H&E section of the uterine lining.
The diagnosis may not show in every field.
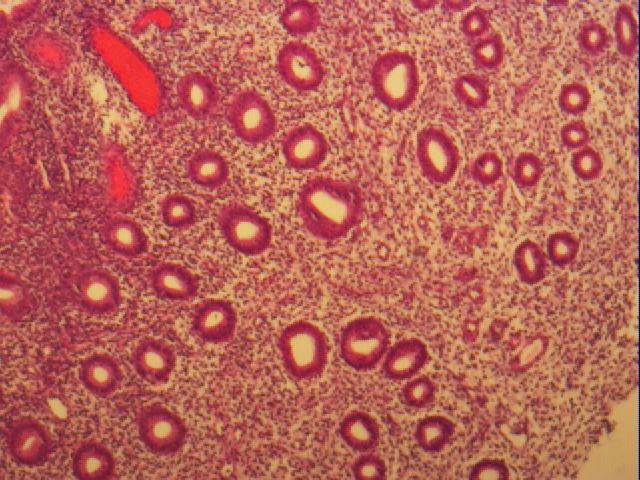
Appearances are of proliferative-phase endometrium.